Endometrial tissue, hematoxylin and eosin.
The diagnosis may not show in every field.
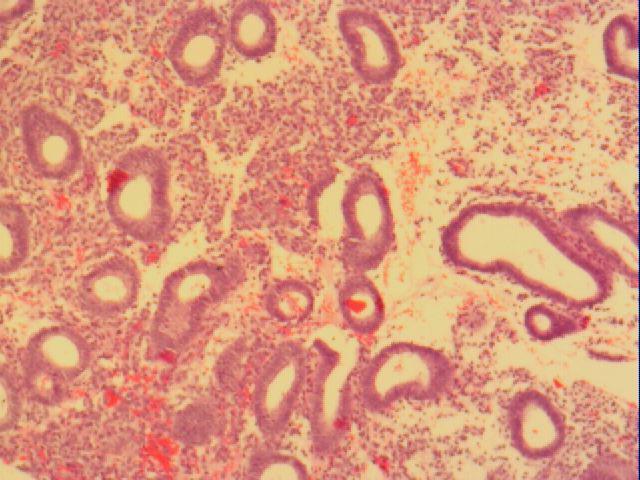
Impression: benign endometrial polyp.